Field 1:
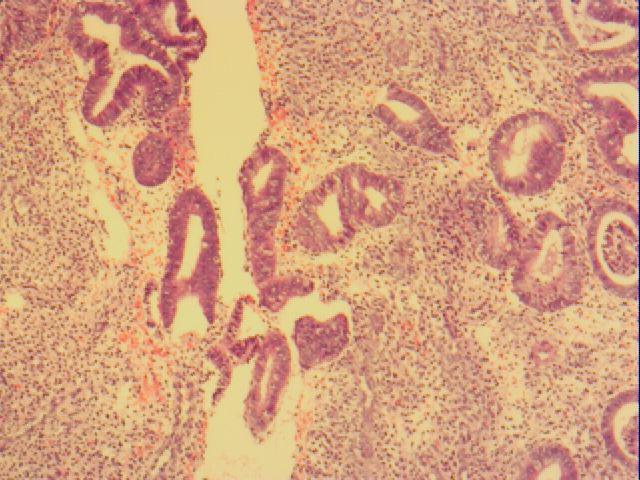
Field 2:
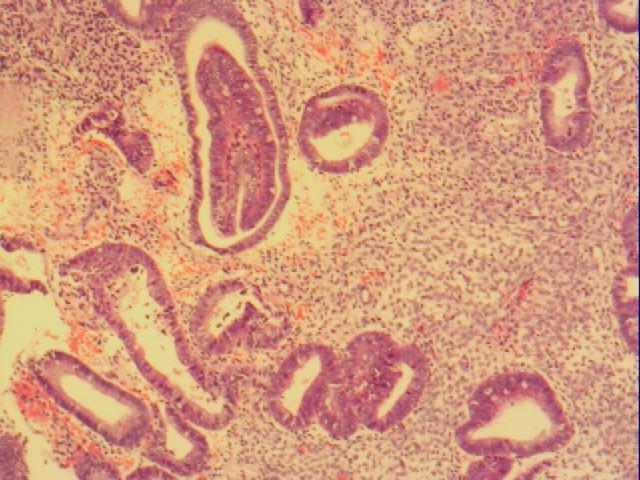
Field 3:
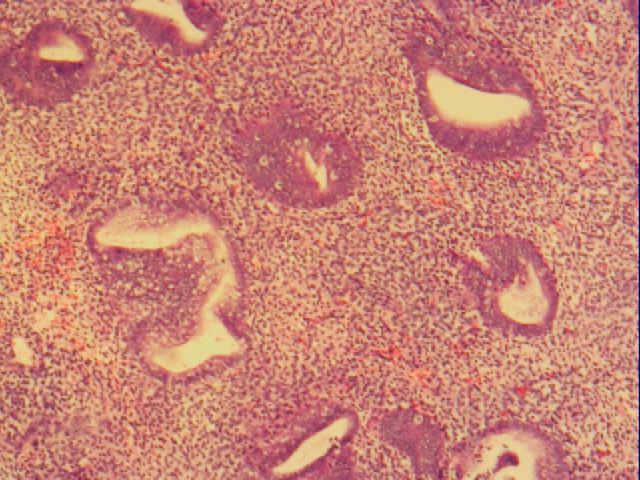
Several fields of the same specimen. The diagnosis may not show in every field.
Endometrial specimen from hysteroscopy or hysterectomy, H&E.
Diagnosis: benign endometrial polyp.